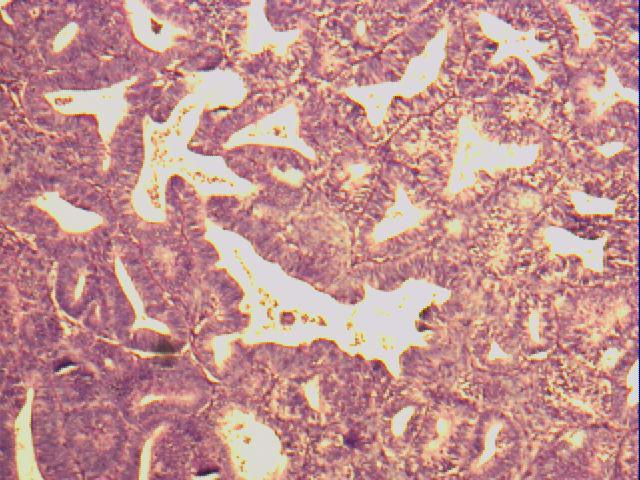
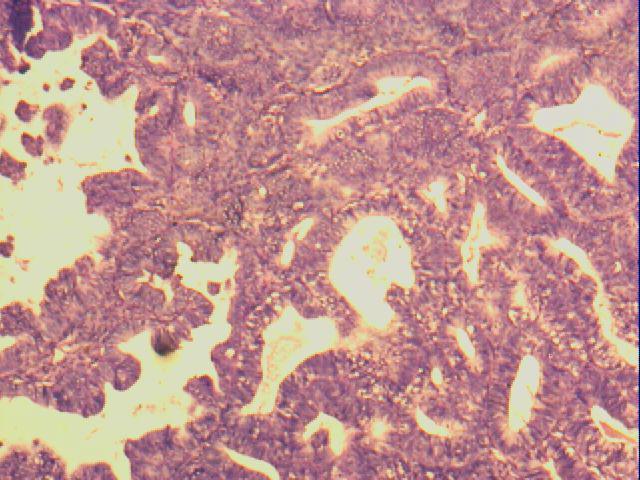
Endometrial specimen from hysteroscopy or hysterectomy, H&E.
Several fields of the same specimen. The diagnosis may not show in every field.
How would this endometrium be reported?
Adenocarcinoma of the endometrium.